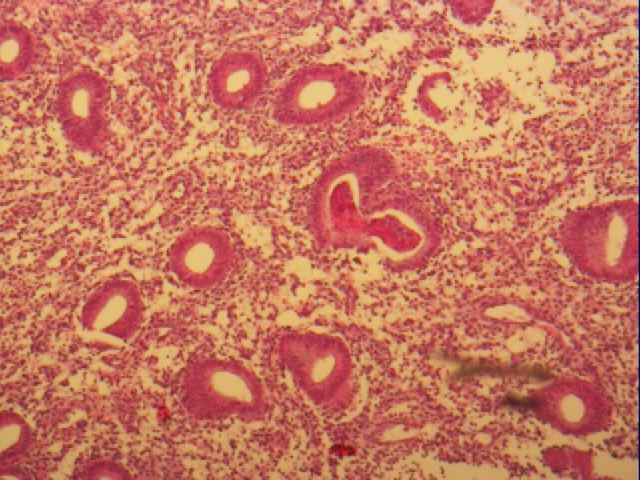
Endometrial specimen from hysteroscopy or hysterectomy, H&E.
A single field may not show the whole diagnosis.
Impression: proliferative-phase endometrium.